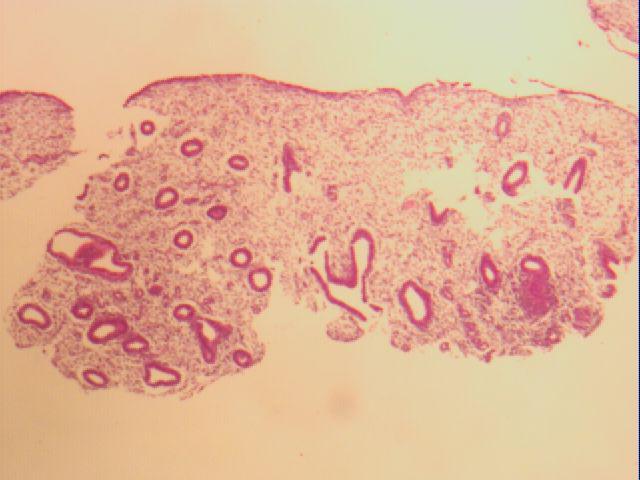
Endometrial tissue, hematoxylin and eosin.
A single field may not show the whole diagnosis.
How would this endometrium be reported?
Benign endometrial polyp.